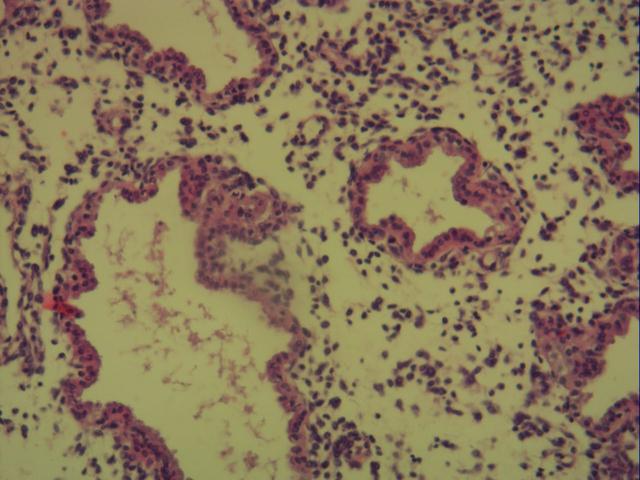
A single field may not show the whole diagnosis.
Endometrial tissue, hematoxylin and eosin.
Appearances are of secretory-phase endometrium.